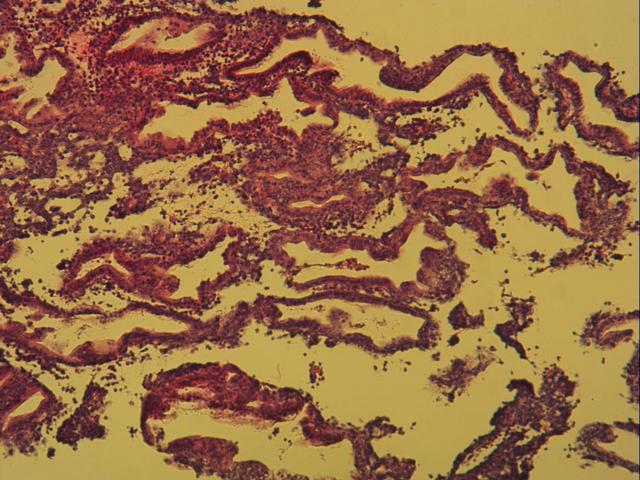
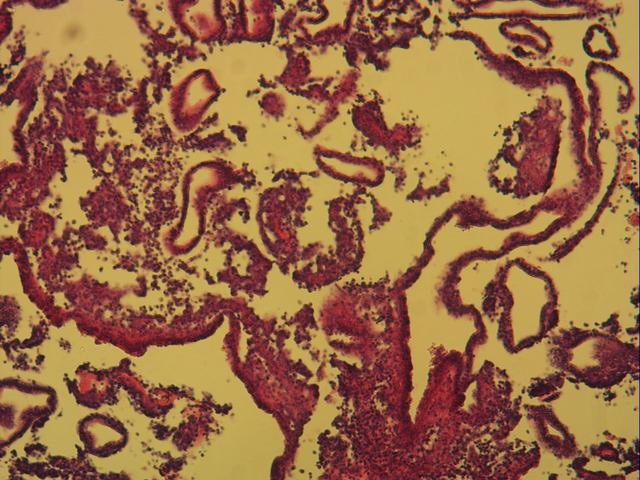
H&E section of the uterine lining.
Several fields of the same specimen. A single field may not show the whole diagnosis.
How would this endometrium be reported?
Normal endometrium, menstrual phase.